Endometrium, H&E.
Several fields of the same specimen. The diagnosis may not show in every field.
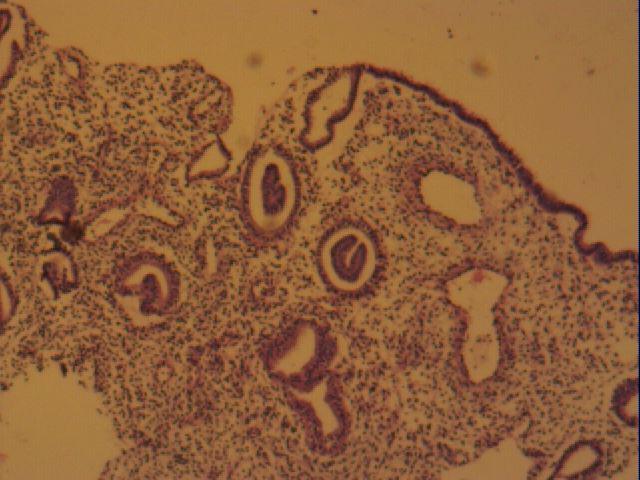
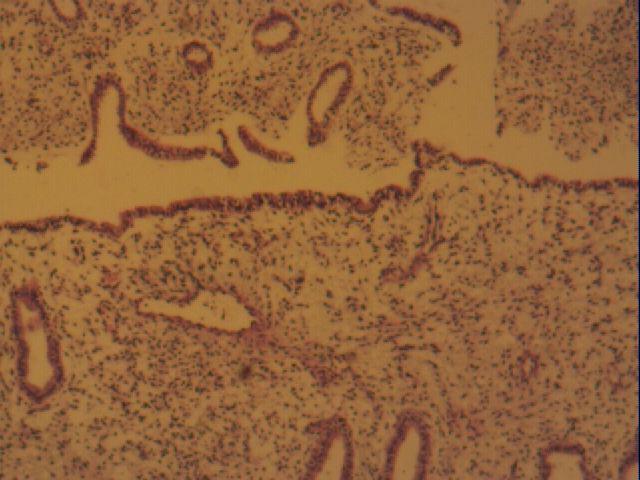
The findings are those of normal proliferative endometrium.